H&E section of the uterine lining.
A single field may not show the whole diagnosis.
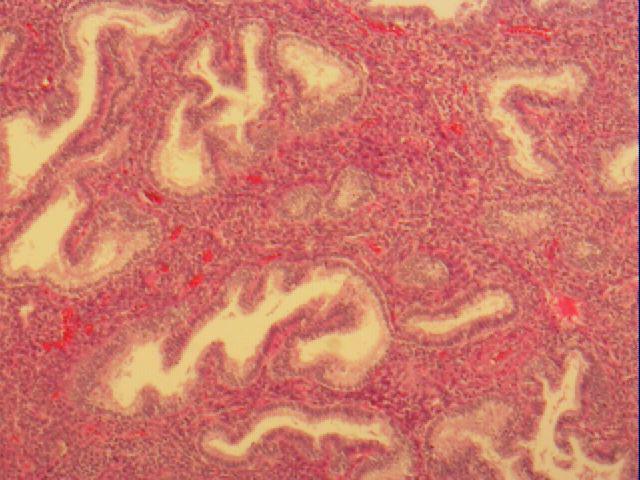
Impression: normal secretory endometrium.